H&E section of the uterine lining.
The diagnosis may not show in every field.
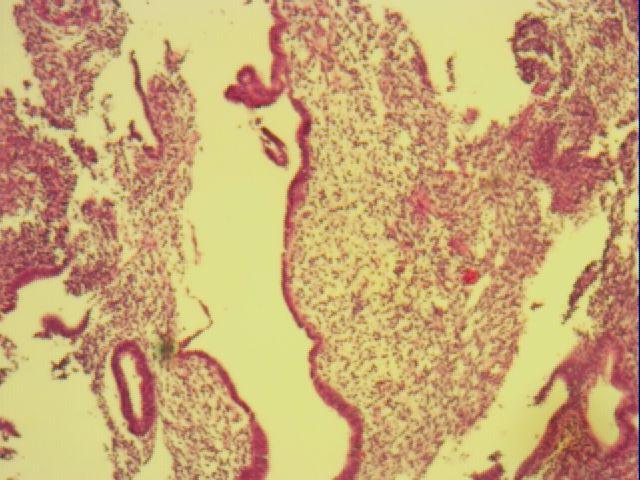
Appearances are of an endometrial polyp.